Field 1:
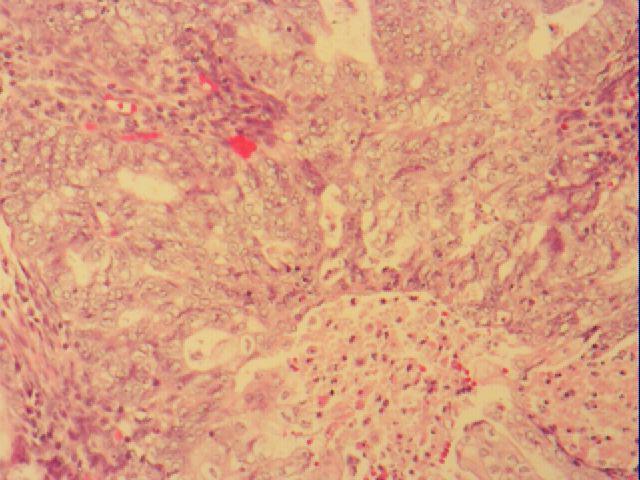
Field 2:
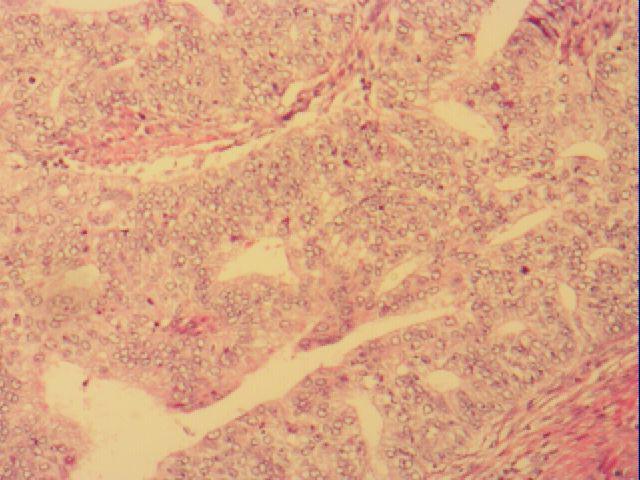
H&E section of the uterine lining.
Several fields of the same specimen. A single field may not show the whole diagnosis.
Diagnosis: endometrial adenocarcinoma.